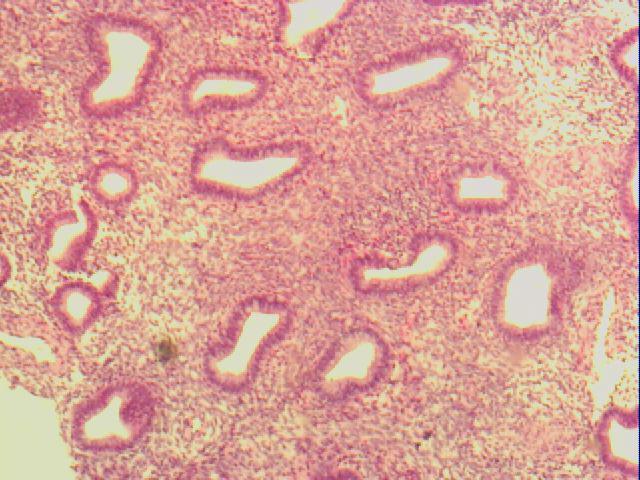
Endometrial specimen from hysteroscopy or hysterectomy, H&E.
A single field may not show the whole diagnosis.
Impression: benign endometrial polyp.